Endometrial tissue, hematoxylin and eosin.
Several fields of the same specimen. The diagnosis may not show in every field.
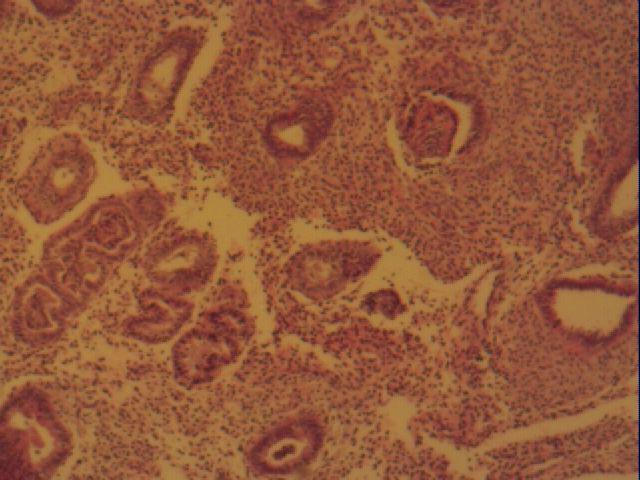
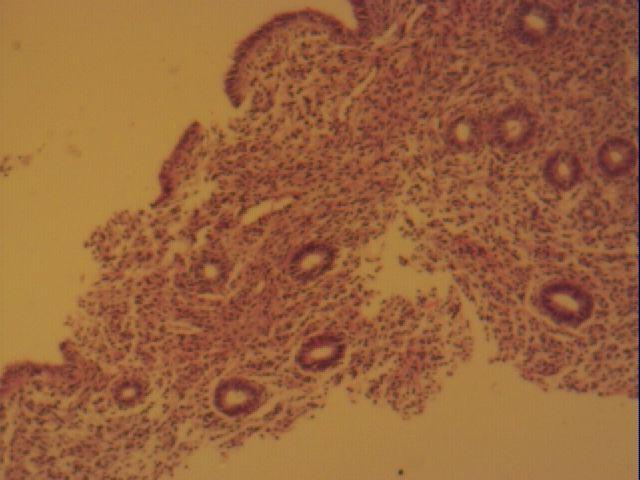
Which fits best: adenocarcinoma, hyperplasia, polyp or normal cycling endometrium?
Normal cycling endometrium.
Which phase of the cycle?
Proliferative.